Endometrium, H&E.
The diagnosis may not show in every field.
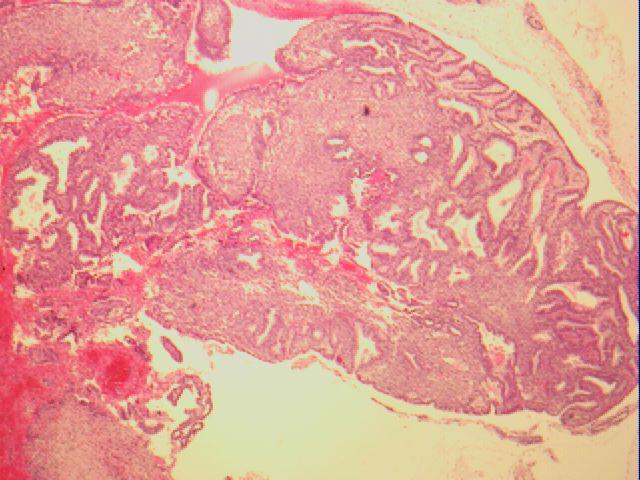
Appearances are of endometrial hyperplasia, complex pattern.